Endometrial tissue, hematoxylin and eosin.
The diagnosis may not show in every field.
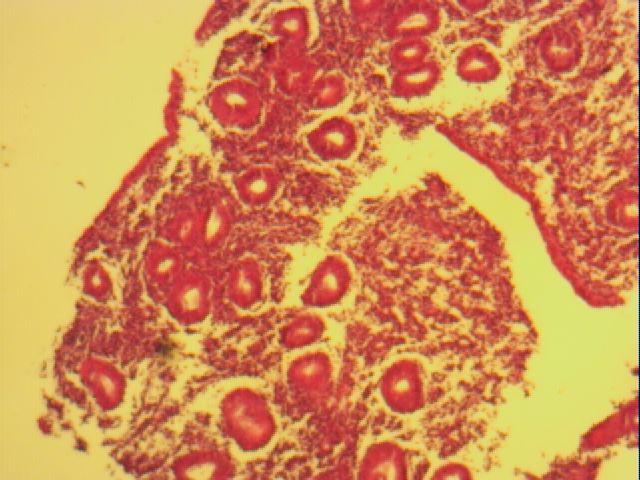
Diagnosis: endometrial polyp.